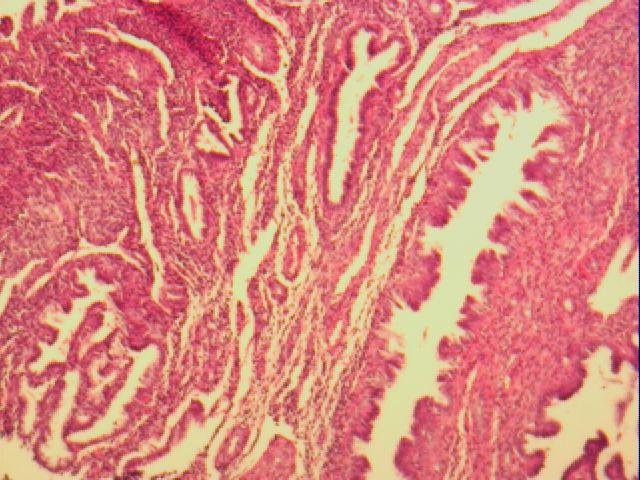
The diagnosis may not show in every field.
Endometrial specimen from hysteroscopy or hysterectomy, H&E.
The findings are those of secretory-phase endometrium.